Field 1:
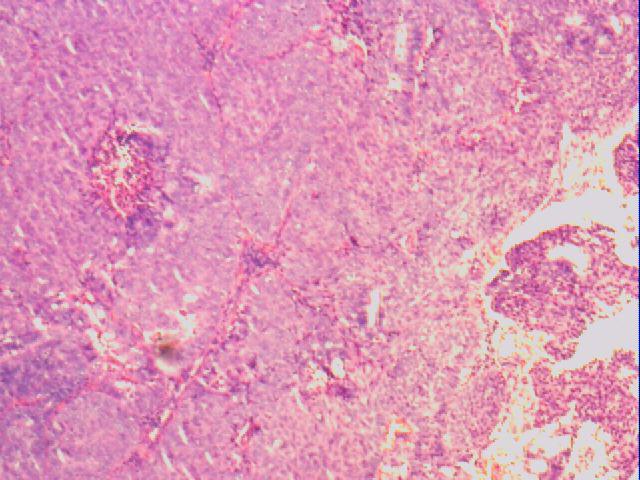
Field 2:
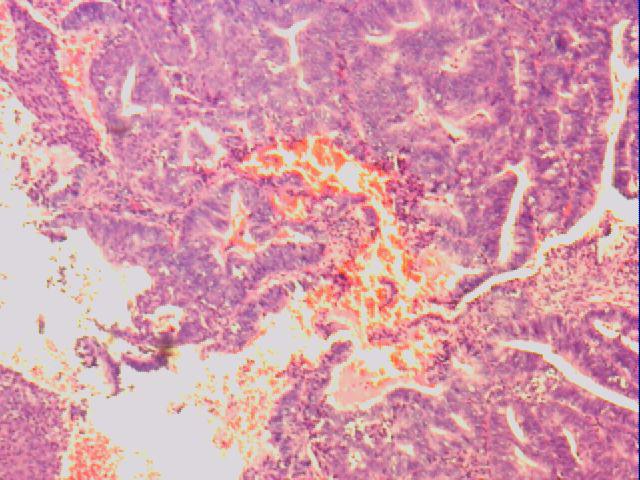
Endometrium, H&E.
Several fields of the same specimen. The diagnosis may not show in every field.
Diagnosis: endometrial adenocarcinoma.